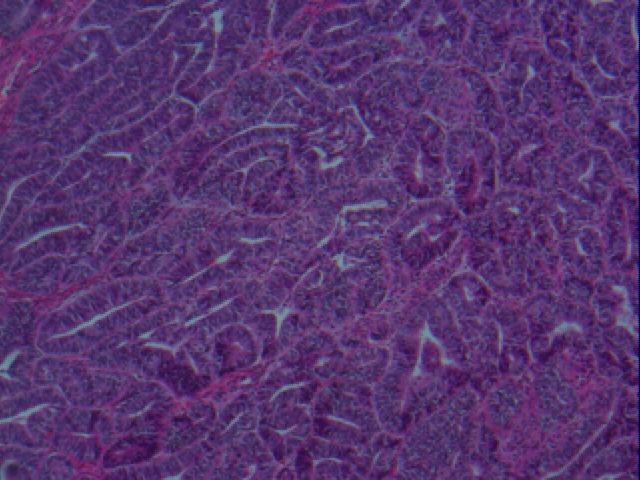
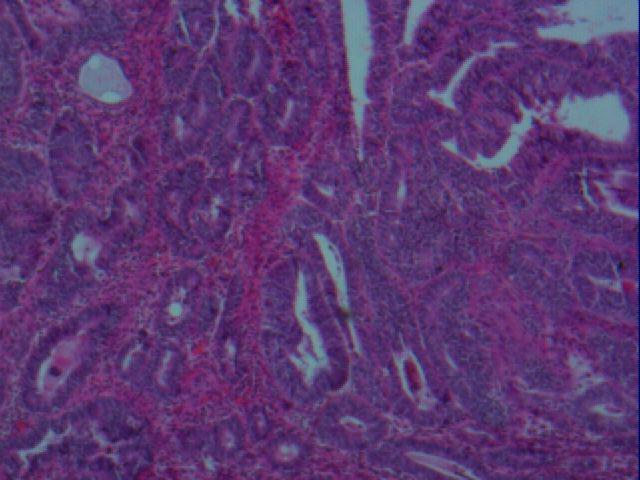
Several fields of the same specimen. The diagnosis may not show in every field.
H&E section of the uterine lining.
The findings are those of adenocarcinoma of the endometrium.